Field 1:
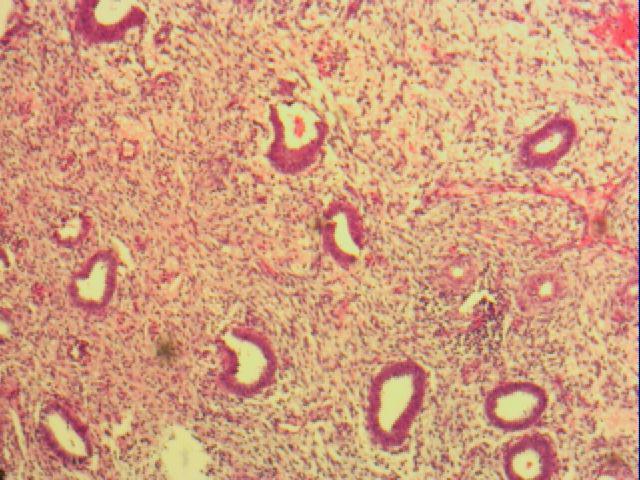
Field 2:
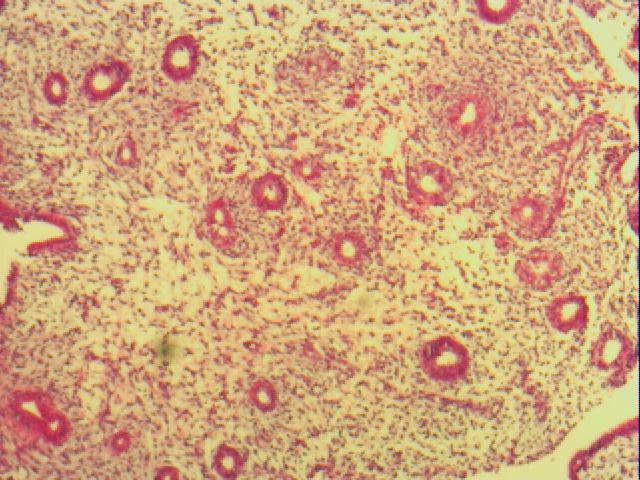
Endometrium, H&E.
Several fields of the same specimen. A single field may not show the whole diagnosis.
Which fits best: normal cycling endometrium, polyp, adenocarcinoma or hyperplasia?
Polyp.